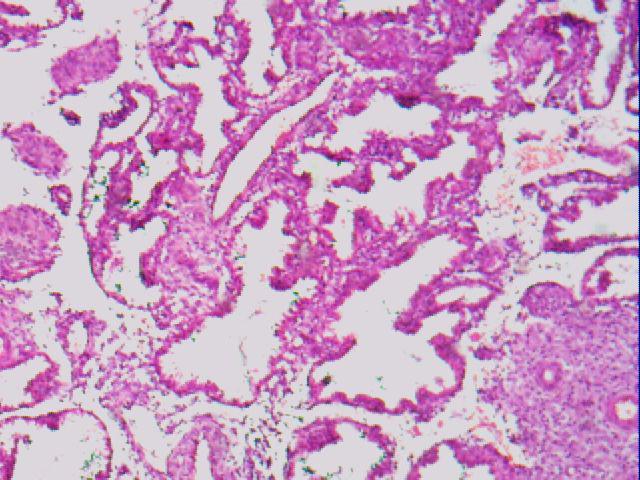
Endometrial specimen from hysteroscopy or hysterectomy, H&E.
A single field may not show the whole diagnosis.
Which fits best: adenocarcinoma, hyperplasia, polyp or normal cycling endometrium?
Normal cycling endometrium.
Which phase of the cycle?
Secretory.